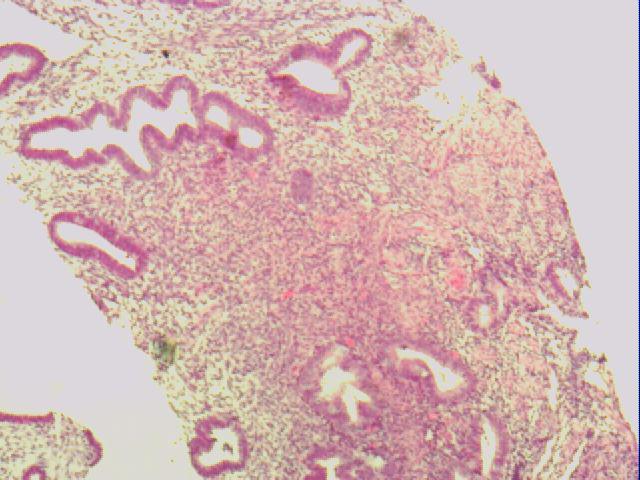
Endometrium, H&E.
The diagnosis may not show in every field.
Diagnosis: proliferative-phase endometrium.